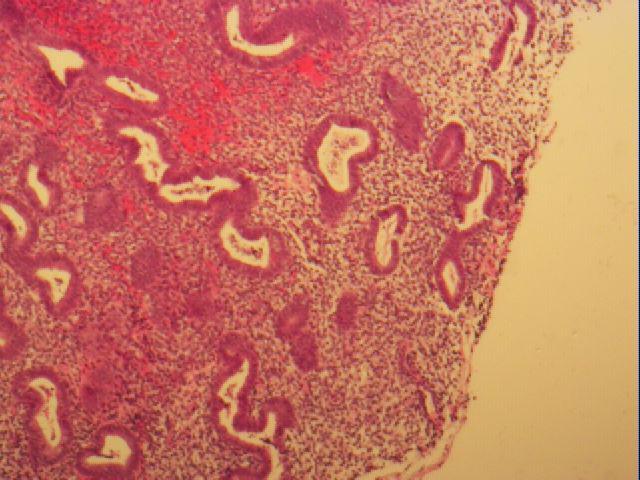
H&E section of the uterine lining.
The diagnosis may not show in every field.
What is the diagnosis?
Proliferative-phase endometrium.